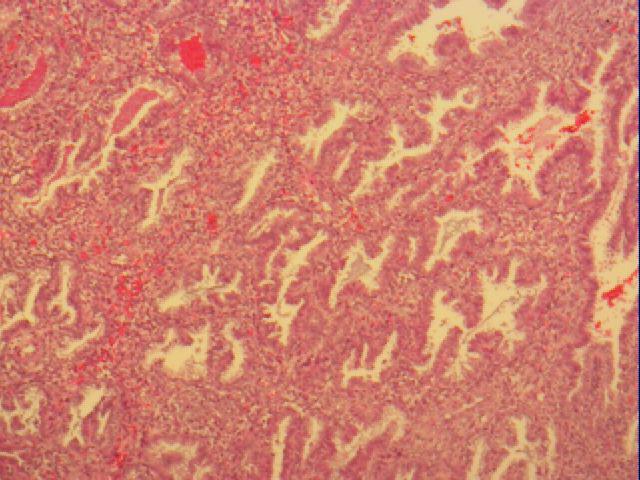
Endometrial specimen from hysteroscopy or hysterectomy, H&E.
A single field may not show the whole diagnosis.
Appearances are of normal endometrium, secretory (luteal) phase.